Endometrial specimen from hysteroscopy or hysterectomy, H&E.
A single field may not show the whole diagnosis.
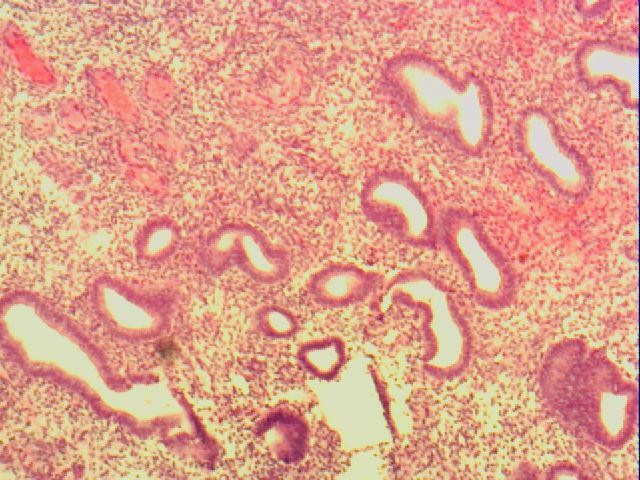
Appearances are of an endometrial polyp.